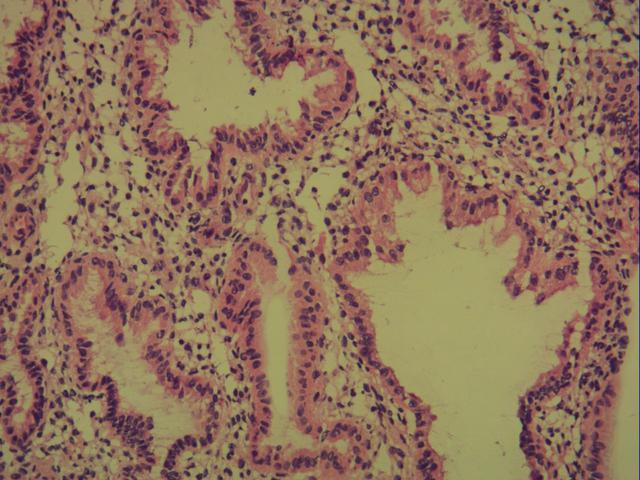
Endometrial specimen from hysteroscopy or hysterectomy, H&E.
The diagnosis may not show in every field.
Appearances are of secretory-phase endometrium.